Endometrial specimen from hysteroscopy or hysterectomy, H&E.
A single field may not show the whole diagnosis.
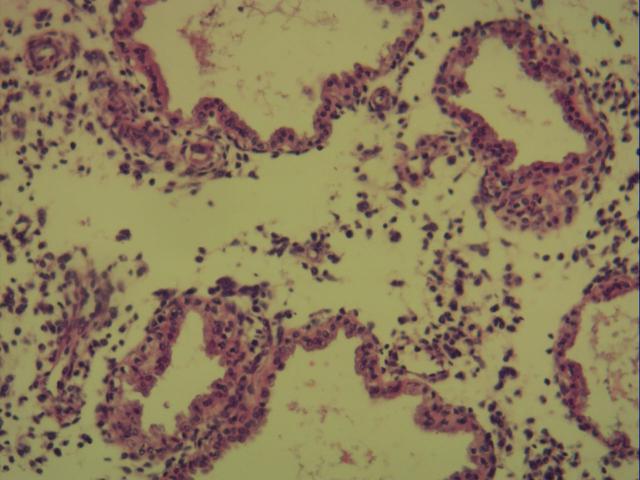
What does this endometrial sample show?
Secretory-phase endometrium.